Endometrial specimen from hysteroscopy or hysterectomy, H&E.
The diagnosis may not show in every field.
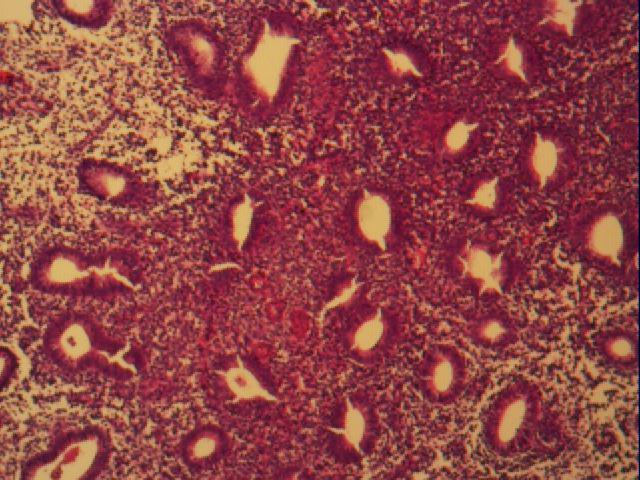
Appearances are of normal proliferative endometrium.